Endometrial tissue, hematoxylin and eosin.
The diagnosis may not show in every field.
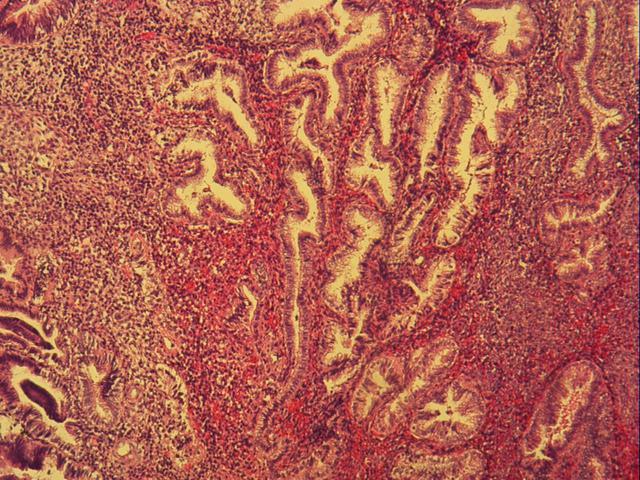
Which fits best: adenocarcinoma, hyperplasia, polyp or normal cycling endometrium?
Normal cycling endometrium.
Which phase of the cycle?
Secretory.